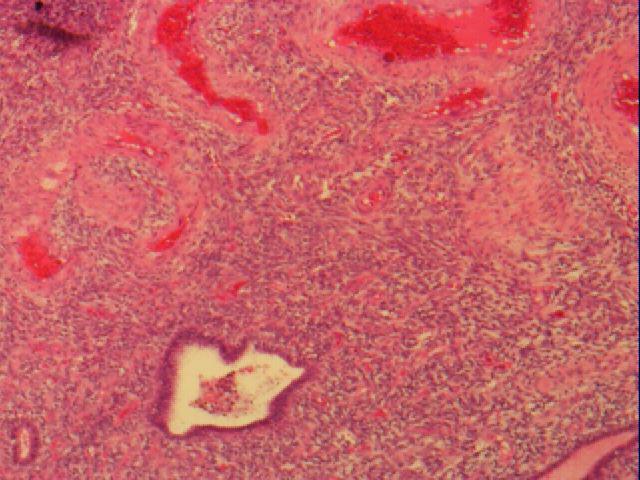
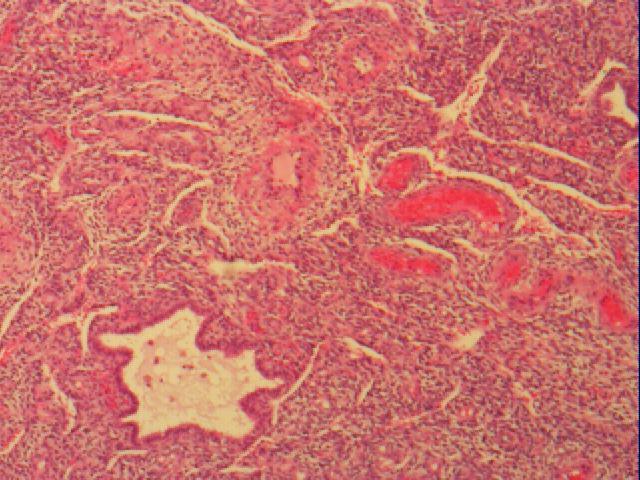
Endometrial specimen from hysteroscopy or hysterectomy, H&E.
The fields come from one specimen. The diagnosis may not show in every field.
The findings are those of a benign endometrial polyp.